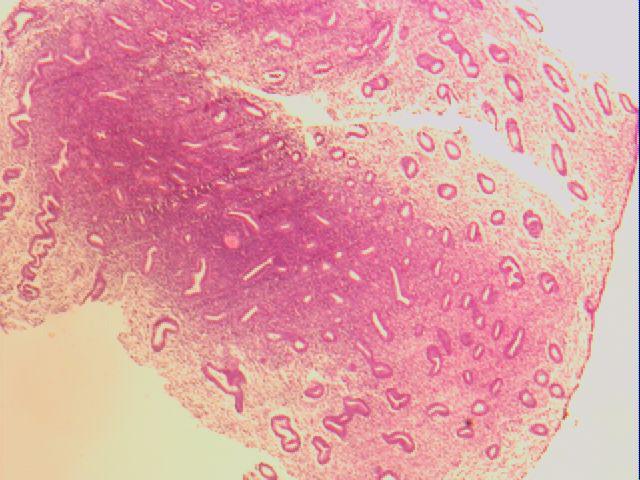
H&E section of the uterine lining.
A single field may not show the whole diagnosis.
Impression: endometrial polyp.